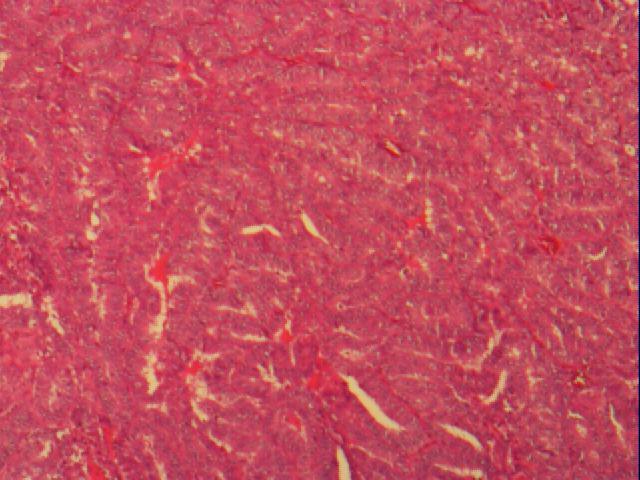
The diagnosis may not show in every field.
Endometrium, H&E.
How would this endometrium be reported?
Endometrial adenocarcinoma.